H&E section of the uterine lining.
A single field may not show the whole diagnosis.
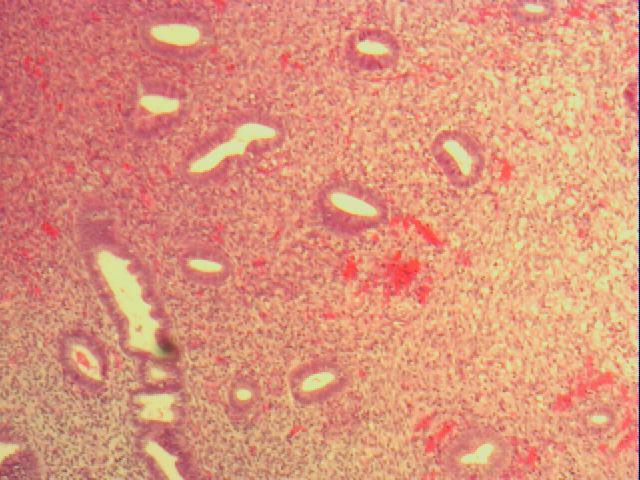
Diagnosis: proliferative-phase endometrium.